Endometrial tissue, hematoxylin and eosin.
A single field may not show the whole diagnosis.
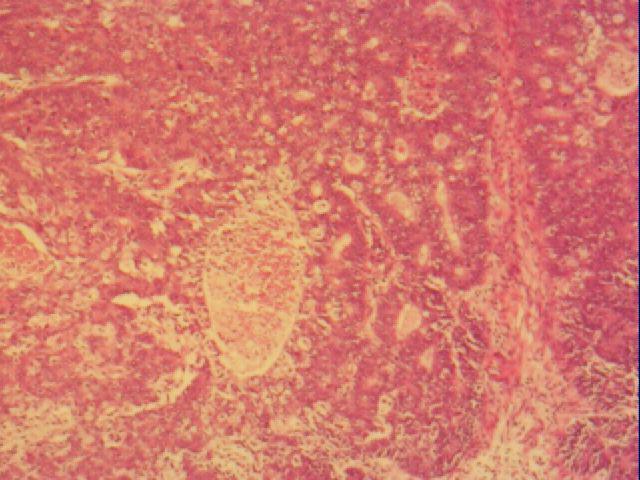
Diagnosis: endometrial adenocarcinoma.